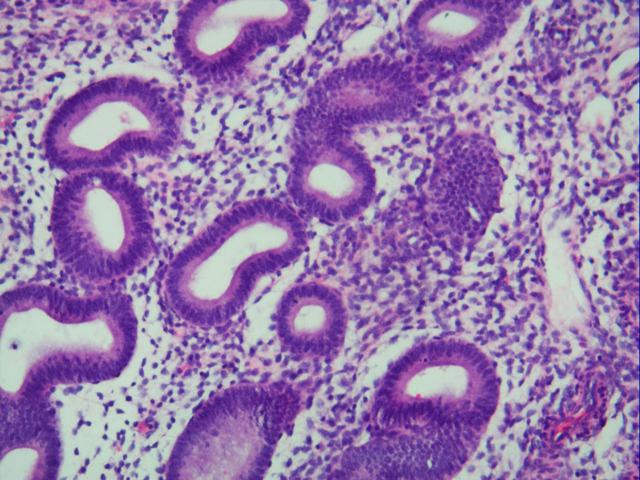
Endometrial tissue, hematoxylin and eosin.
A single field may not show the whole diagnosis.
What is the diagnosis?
Normal endometrium, proliferative (follicular) phase.